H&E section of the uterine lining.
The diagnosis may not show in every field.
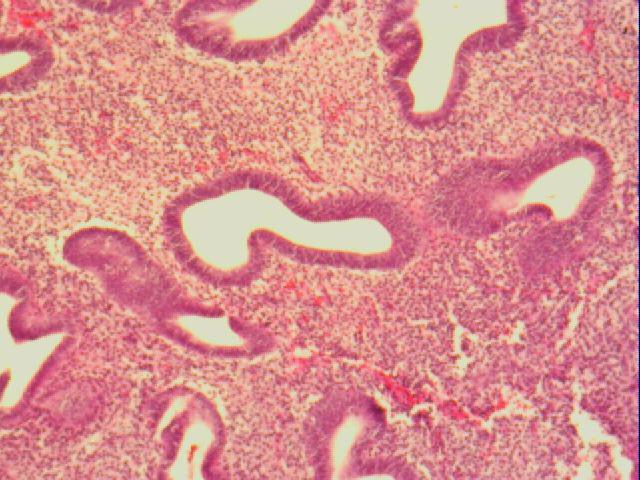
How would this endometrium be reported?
Proliferative-phase endometrium.